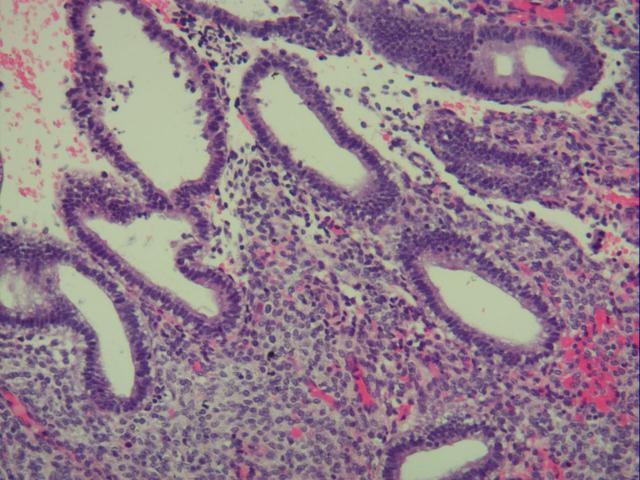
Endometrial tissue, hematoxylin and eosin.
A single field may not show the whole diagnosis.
The findings are those of normal endometrium, secretory (luteal) phase.